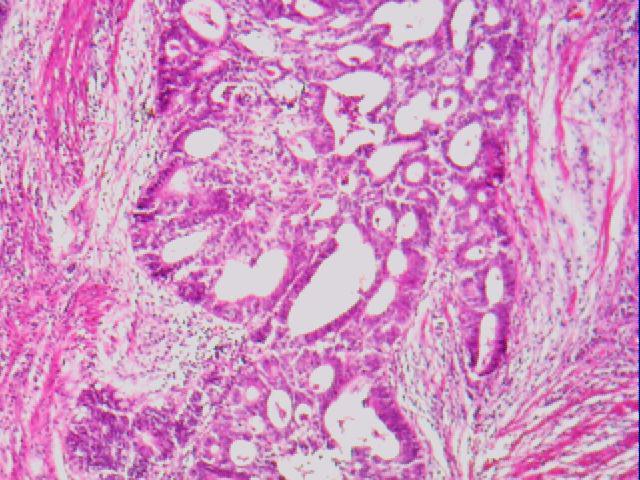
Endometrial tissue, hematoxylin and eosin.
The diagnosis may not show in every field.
Impression: adenocarcinoma of the endometrium.